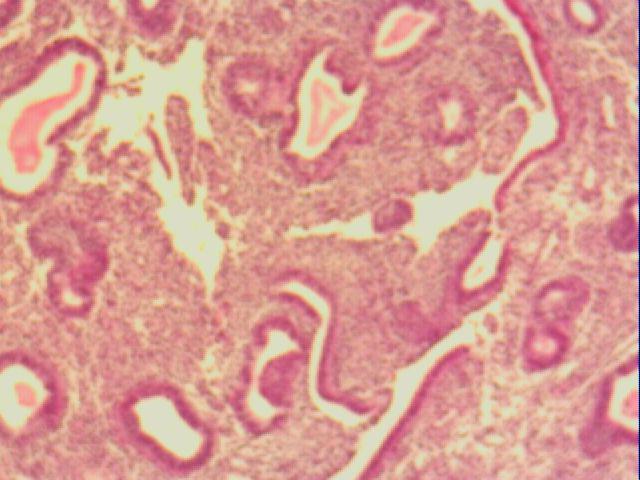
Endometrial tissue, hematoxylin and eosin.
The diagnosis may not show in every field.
Diagnosis: normal proliferative endometrium.